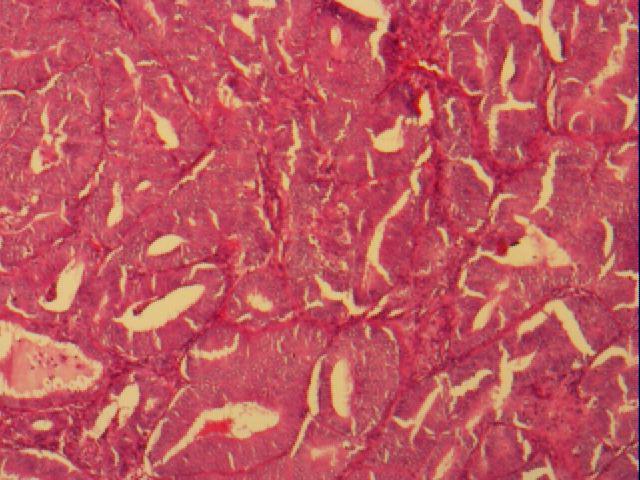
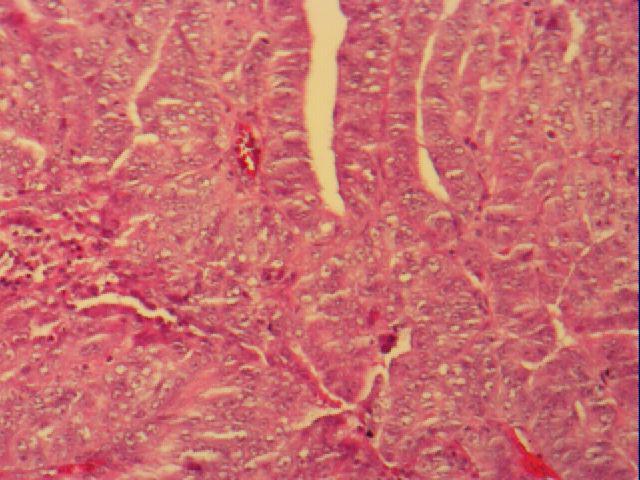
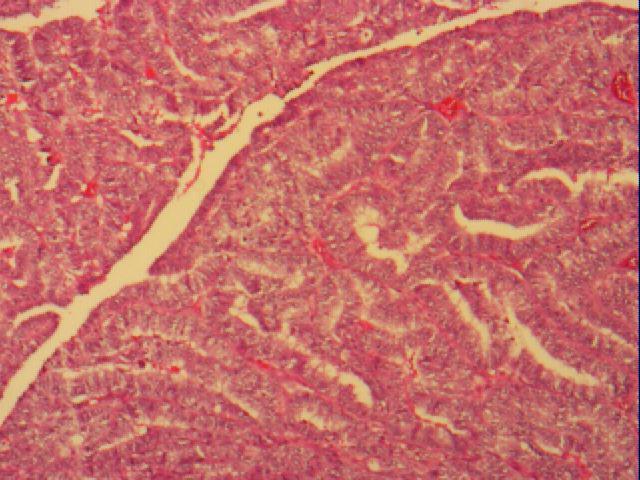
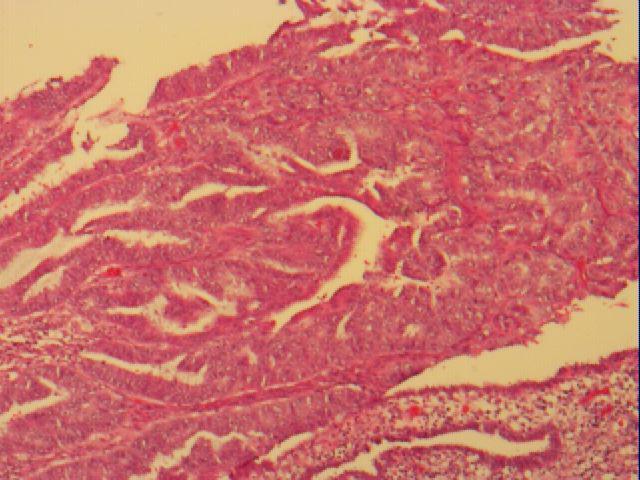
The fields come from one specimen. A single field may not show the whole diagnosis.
Endometrial specimen from hysteroscopy or hysterectomy, H&E.
Impression: endometrial adenocarcinoma.